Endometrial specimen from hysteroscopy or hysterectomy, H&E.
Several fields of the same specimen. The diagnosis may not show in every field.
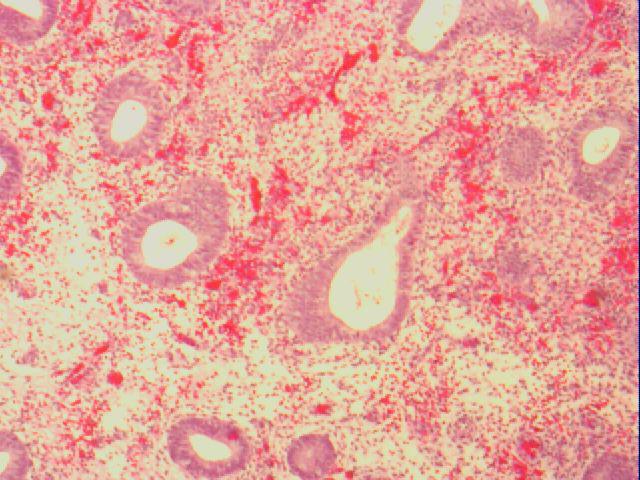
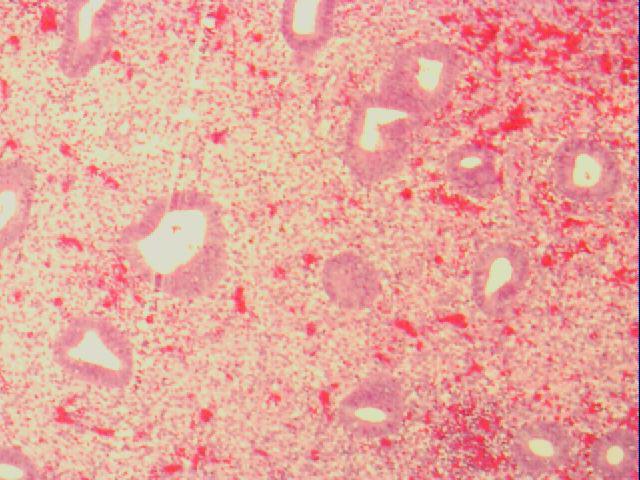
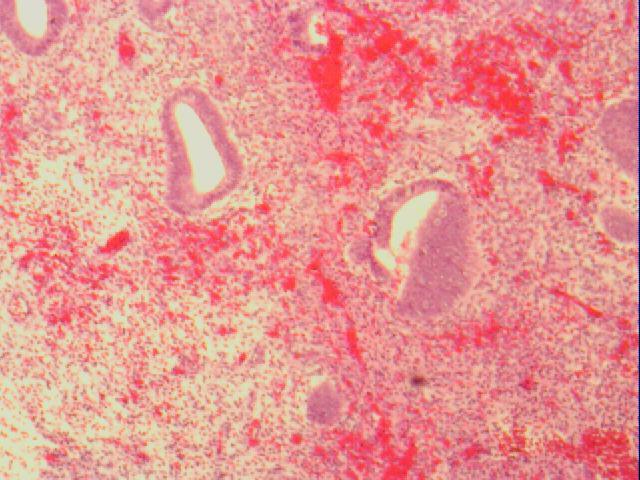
Appearances are of normal proliferative endometrium.